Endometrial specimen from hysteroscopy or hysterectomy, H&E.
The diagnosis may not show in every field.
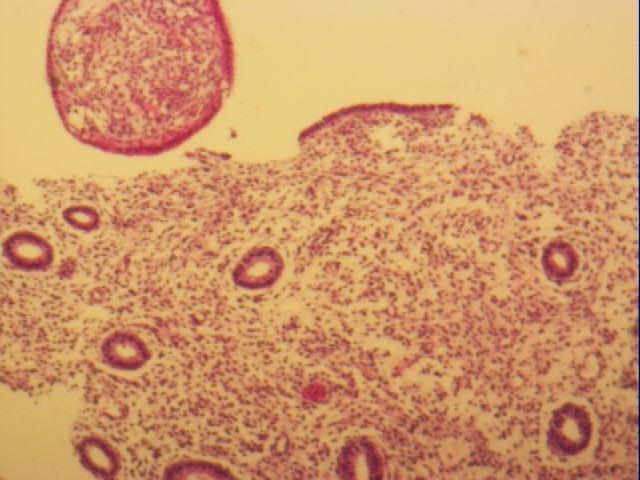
The findings are those of normal proliferative endometrium.